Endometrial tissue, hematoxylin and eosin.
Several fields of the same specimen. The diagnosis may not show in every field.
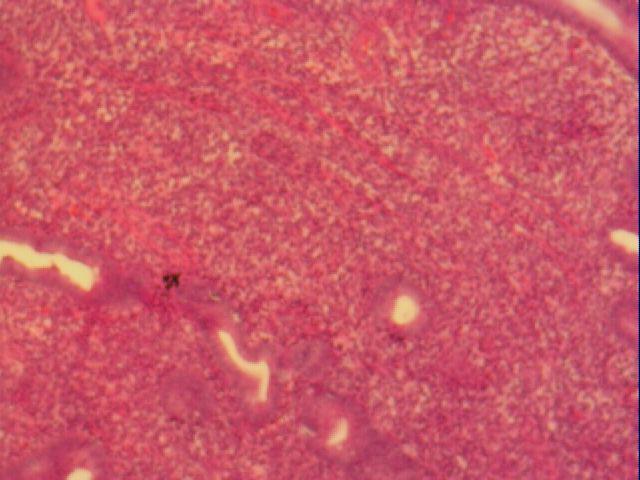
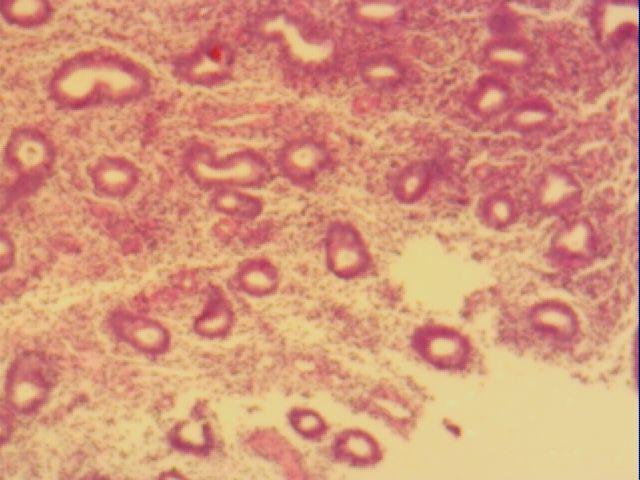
The findings are those of an endometrial polyp.